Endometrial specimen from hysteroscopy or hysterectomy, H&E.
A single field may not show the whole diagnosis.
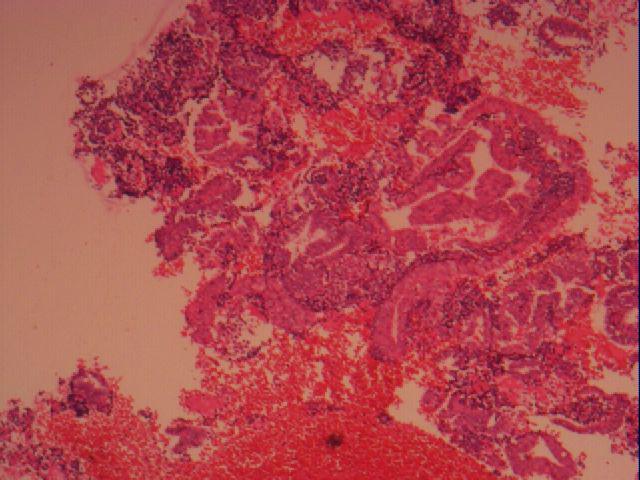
Impression: endometrial hyperplasia, complex pattern.